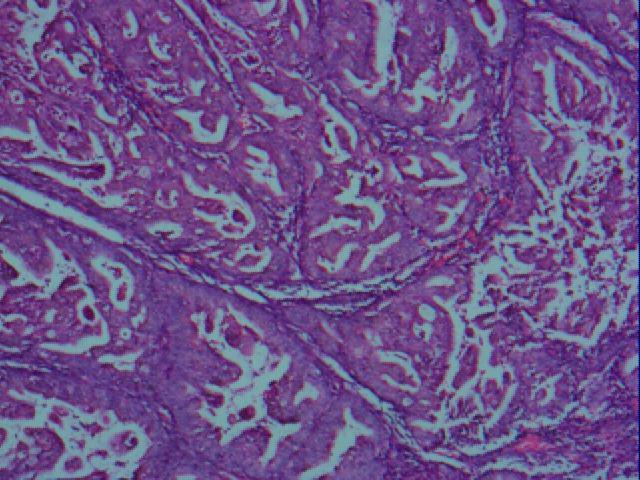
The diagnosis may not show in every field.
Endometrium, H&E.
Impression: endometrial adenocarcinoma.